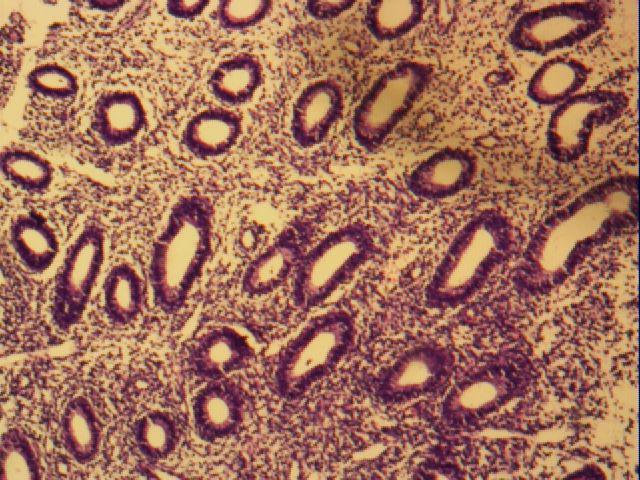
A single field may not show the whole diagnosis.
Endometrium, H&E.
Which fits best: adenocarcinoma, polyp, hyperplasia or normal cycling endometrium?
Normal cycling endometrium.
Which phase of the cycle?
Proliferative.